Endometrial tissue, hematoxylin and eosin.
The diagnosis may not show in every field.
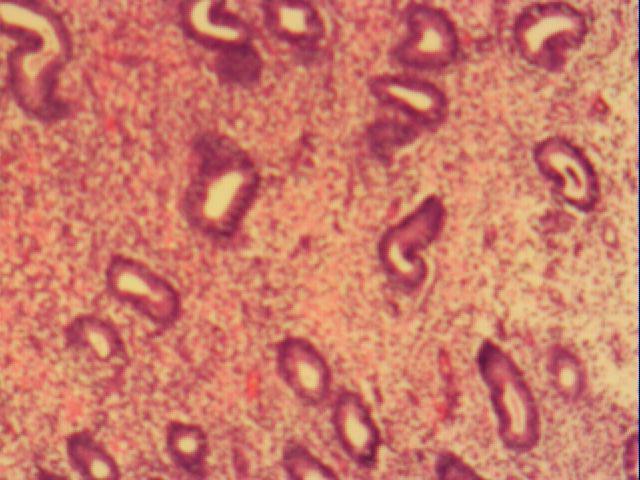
Appearances are of normal proliferative endometrium.